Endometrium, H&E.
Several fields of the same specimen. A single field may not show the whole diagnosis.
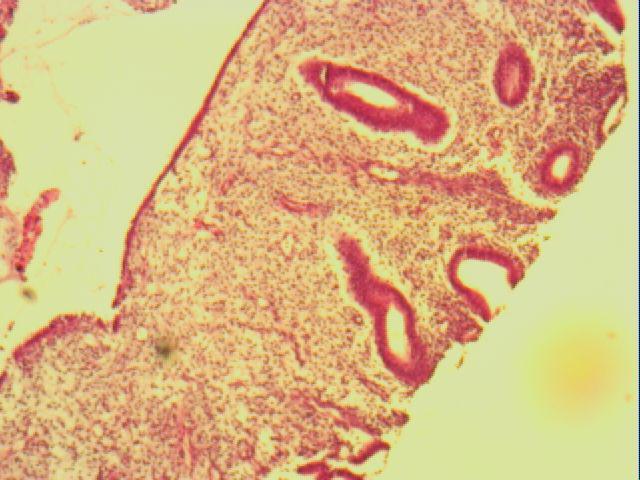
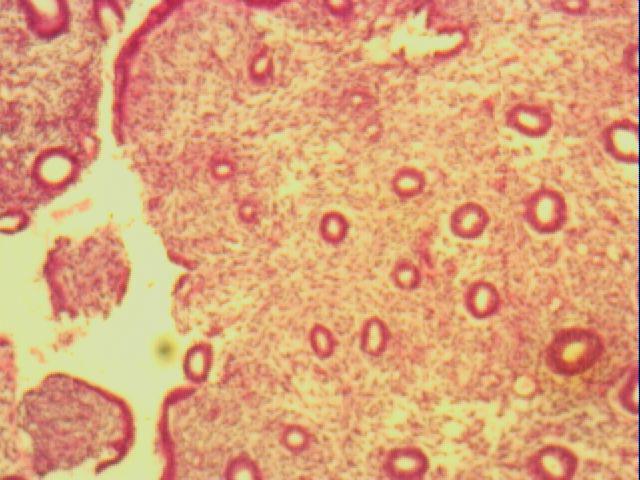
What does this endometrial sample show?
Benign endometrial polyp.